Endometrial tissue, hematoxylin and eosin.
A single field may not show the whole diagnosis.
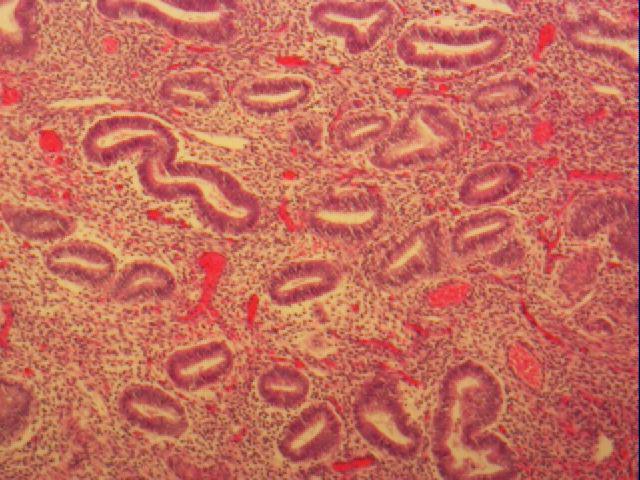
Diagnosis: proliferative-phase endometrium.